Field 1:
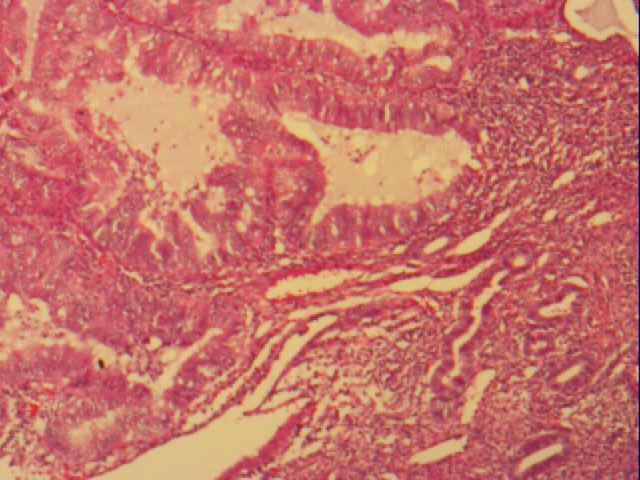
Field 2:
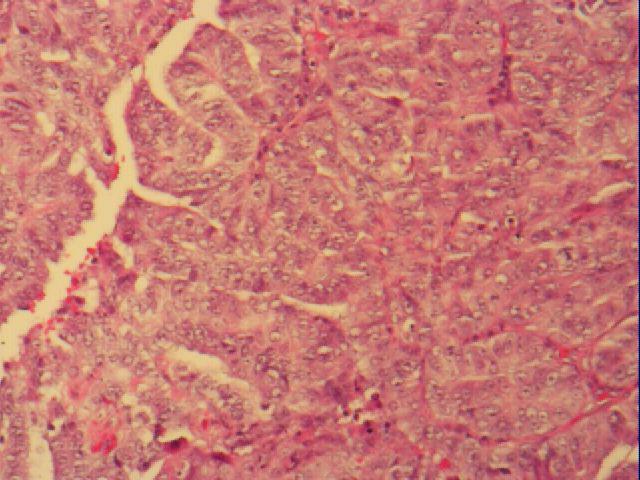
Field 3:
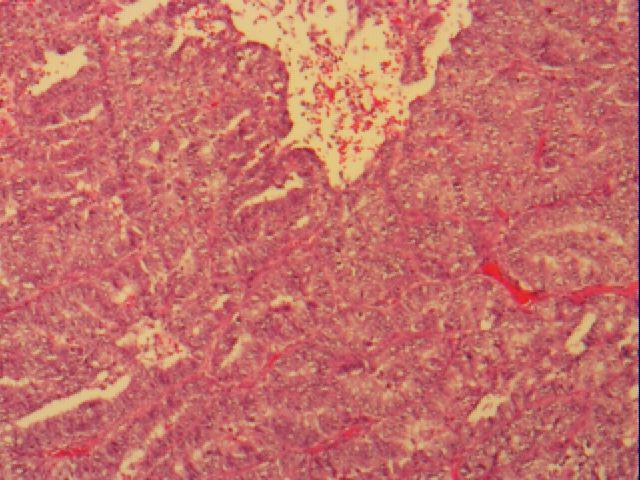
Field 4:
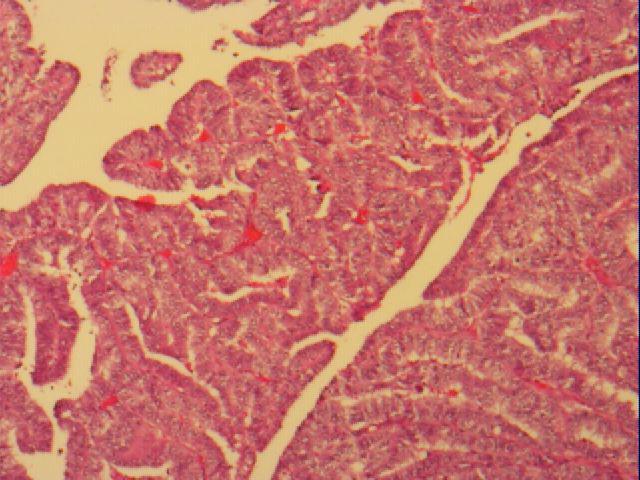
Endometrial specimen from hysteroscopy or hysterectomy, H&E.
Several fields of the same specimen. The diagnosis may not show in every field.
Impression: adenocarcinoma of the endometrium.